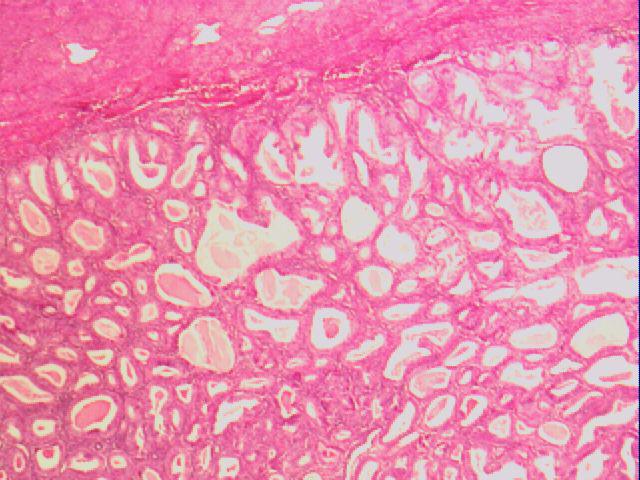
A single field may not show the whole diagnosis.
Endometrium, H&E.
Diagnosis: endometrial adenocarcinoma.